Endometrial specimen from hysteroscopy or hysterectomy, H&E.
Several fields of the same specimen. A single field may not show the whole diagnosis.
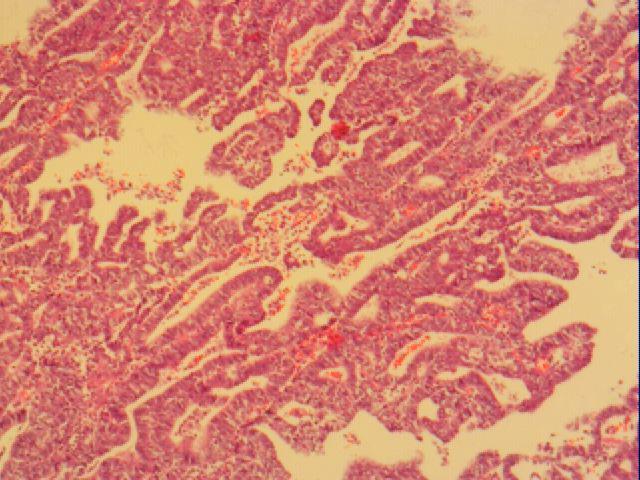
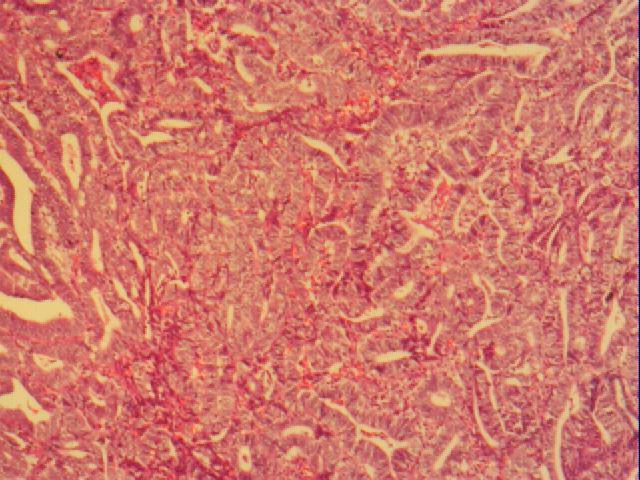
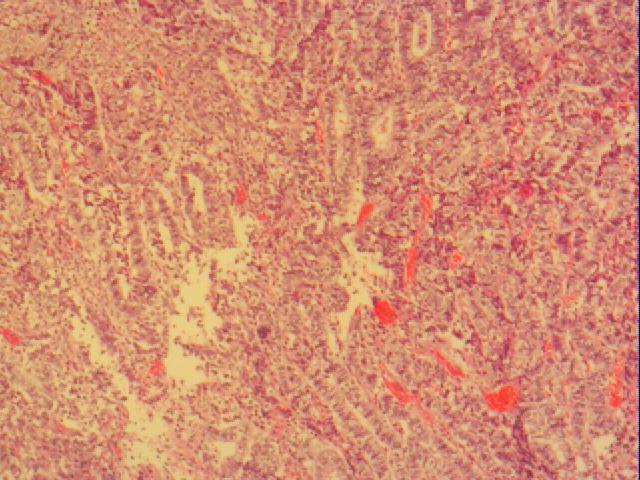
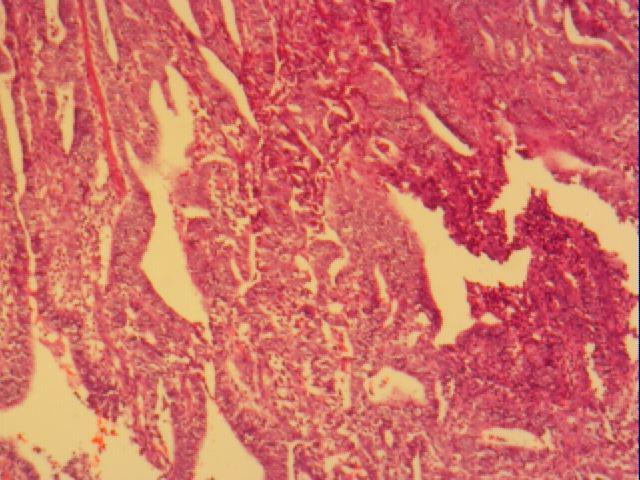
The tissue shows adenocarcinoma of the endometrium.